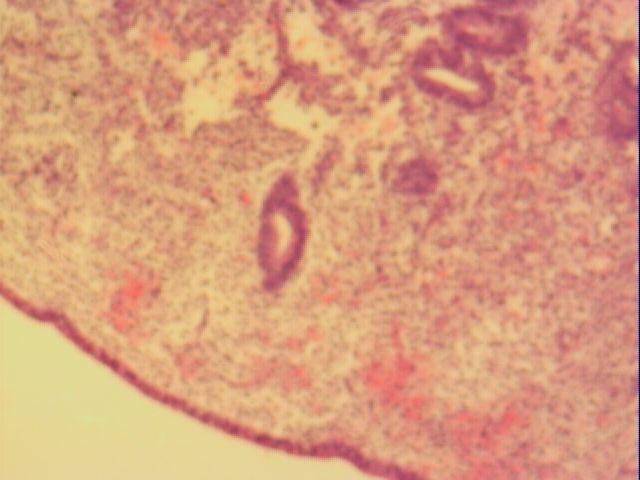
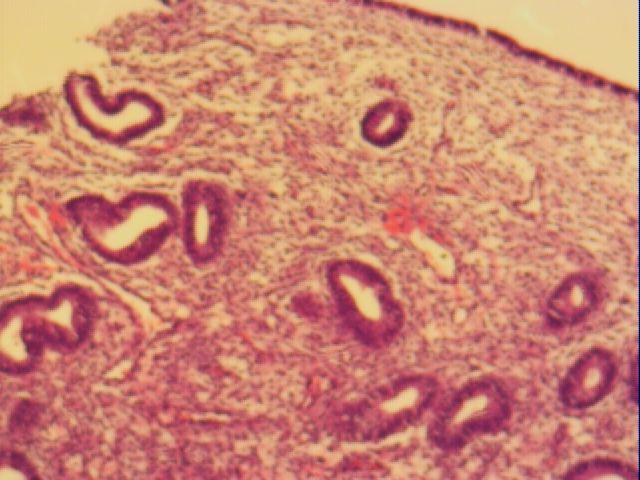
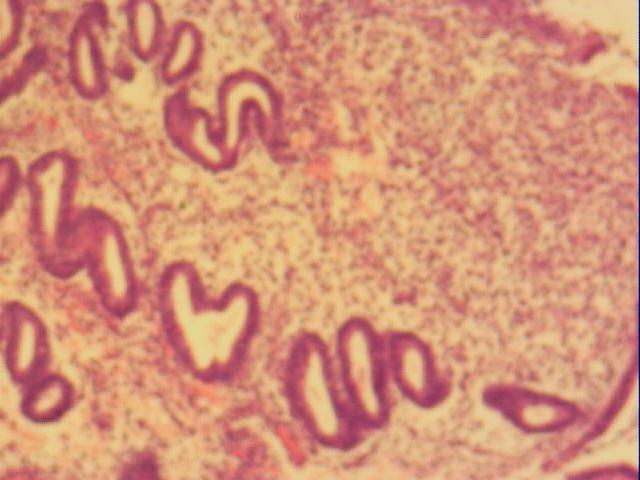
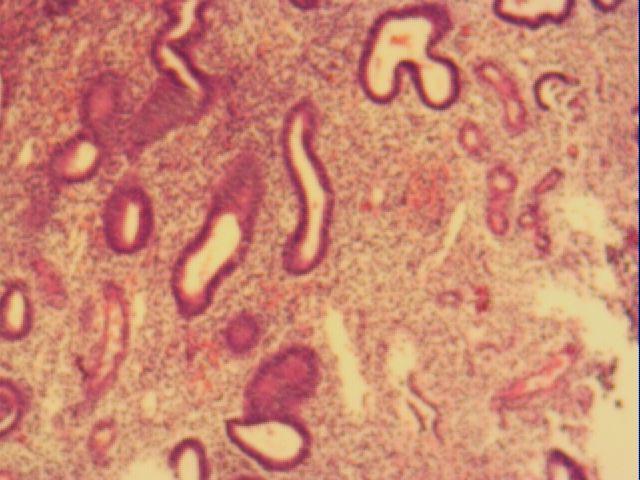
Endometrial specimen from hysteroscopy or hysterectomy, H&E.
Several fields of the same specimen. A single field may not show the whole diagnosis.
Diagnosis: endometrial polyp.